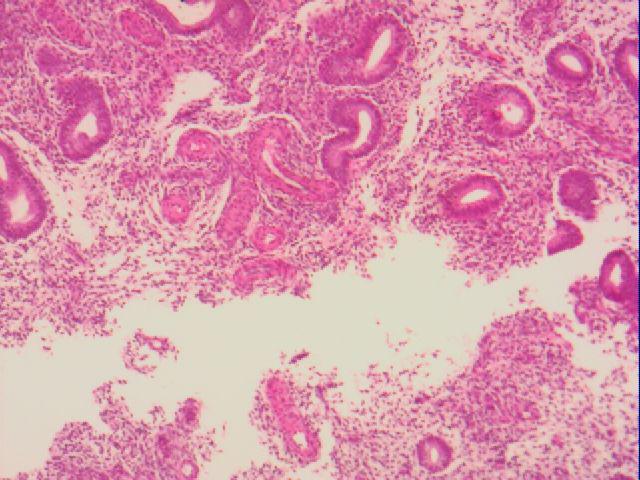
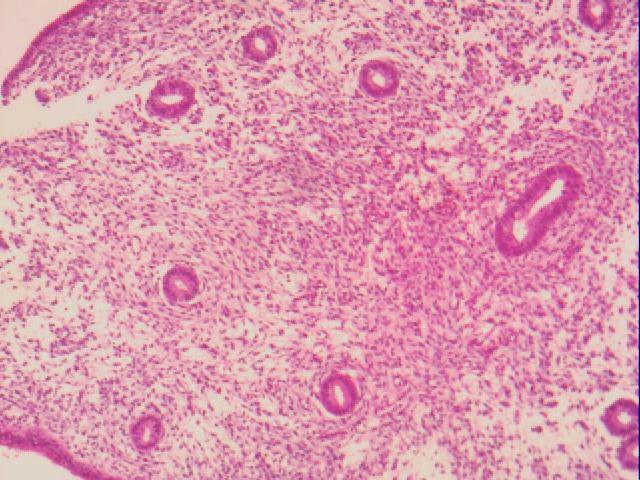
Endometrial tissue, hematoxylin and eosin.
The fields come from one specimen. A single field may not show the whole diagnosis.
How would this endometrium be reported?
Endometrial polyp.